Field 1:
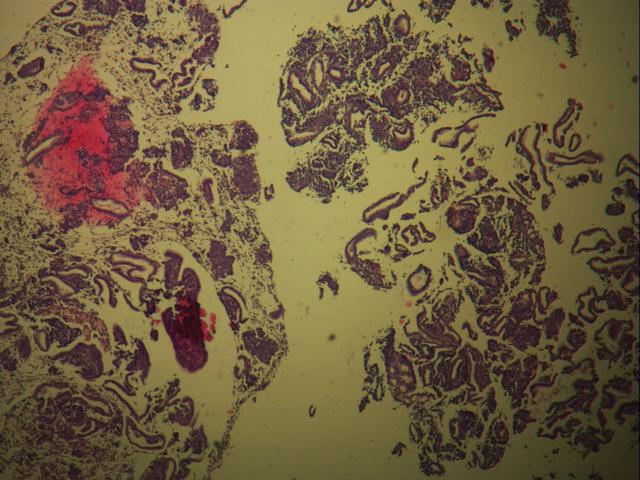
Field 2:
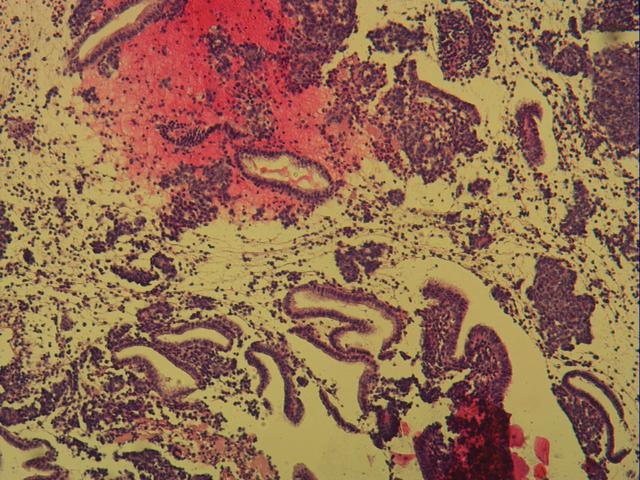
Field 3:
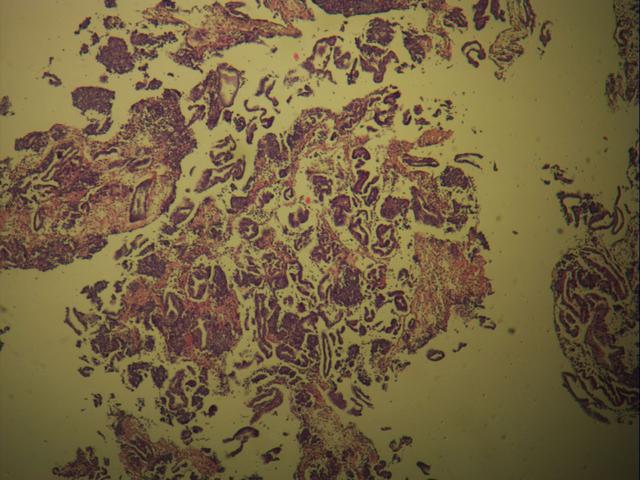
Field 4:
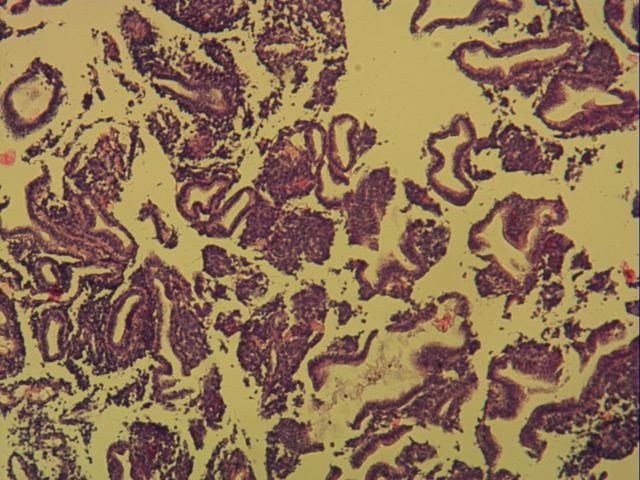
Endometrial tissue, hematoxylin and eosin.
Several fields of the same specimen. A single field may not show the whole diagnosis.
Impression: normal endometrium, menstrual phase.